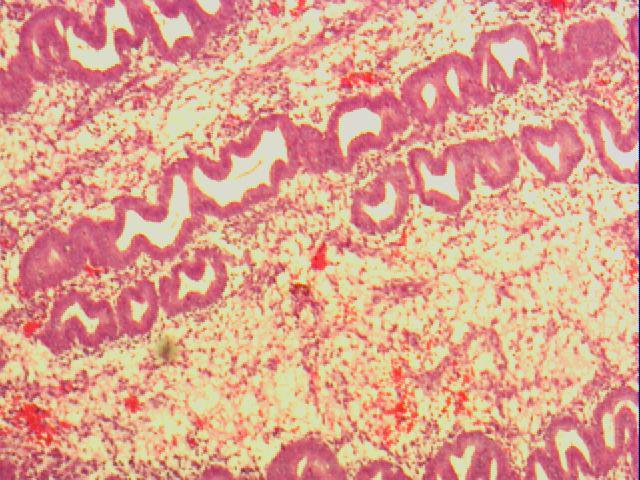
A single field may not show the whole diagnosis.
H&E section of the uterine lining.
Impression: benign endometrial polyp.